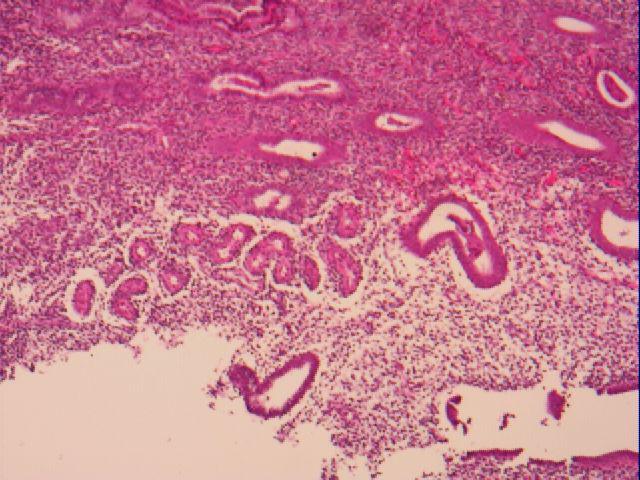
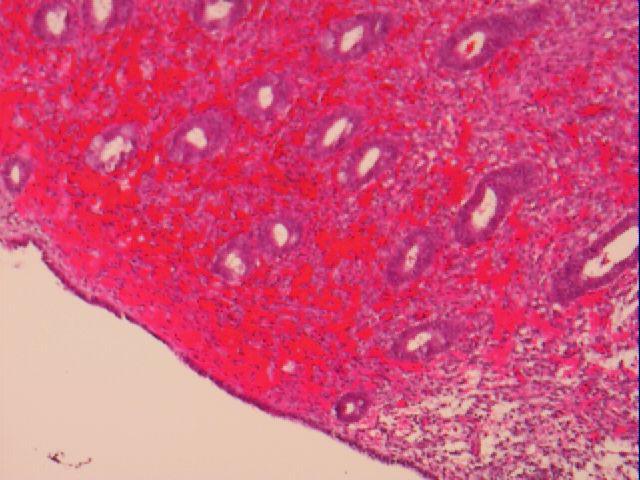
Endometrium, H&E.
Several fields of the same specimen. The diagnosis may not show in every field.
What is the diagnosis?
Benign endometrial polyp.